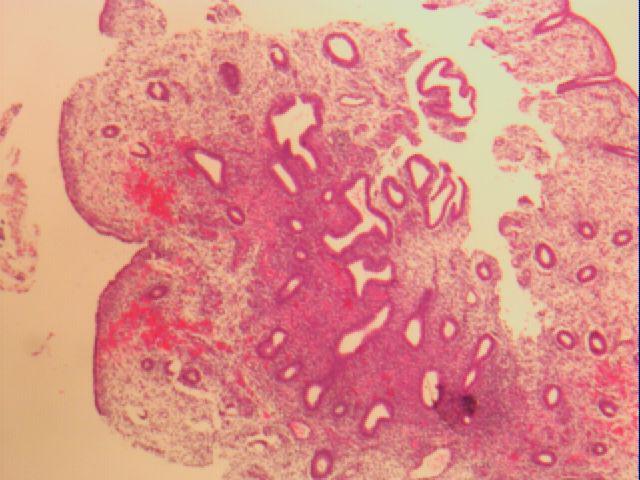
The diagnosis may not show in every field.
Endometrial specimen from hysteroscopy or hysterectomy, H&E.
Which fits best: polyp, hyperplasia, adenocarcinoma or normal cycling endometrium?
Polyp.